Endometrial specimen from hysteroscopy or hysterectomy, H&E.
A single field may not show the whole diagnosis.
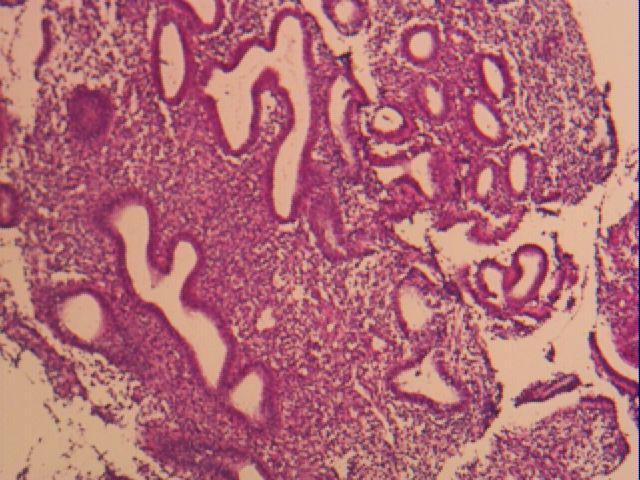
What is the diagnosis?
Proliferative-phase endometrium.